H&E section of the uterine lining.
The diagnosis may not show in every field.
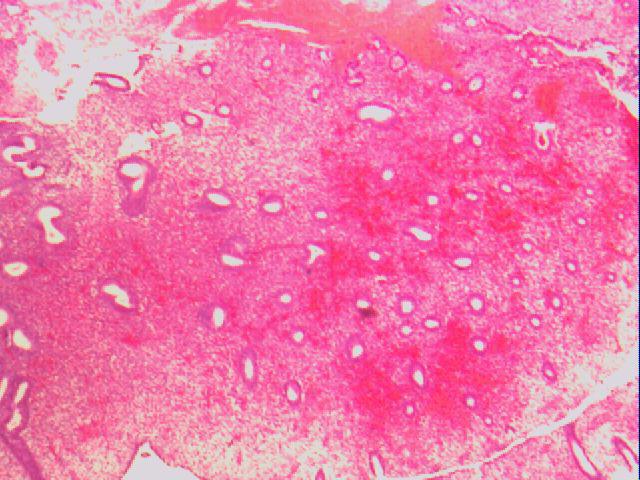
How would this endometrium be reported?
Normal proliferative endometrium.